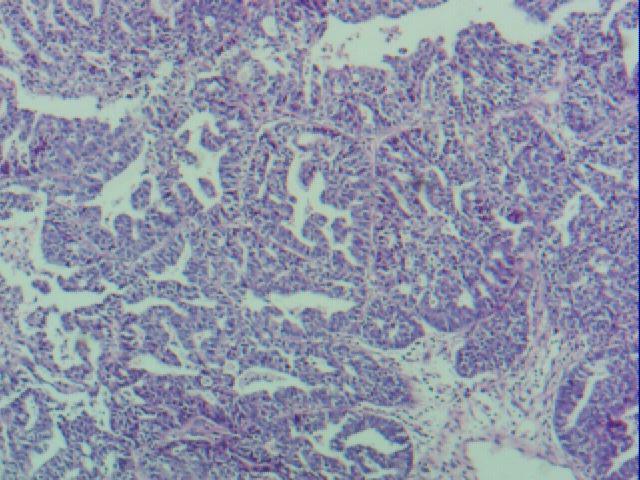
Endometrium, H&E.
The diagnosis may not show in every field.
Appearances are of endometrial adenocarcinoma.